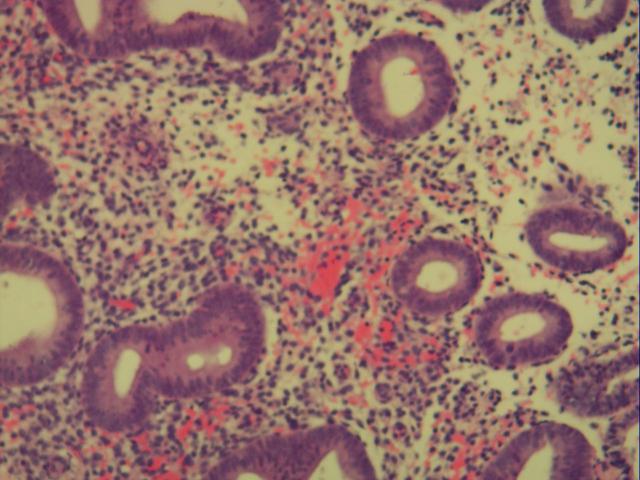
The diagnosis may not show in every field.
Endometrial specimen from hysteroscopy or hysterectomy, H&E.
Diagnosis: proliferative-phase endometrium.